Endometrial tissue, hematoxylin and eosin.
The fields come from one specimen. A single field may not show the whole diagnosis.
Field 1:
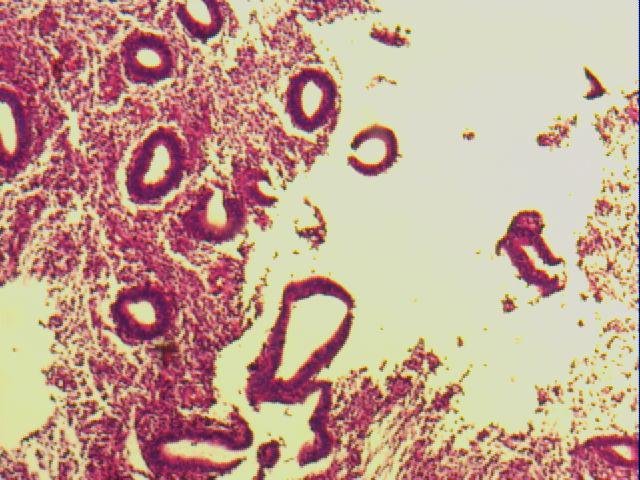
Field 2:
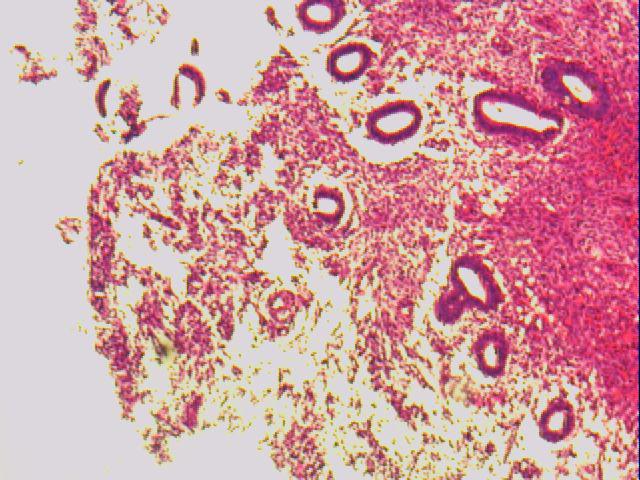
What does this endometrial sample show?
Normal endometrium, proliferative (follicular) phase.